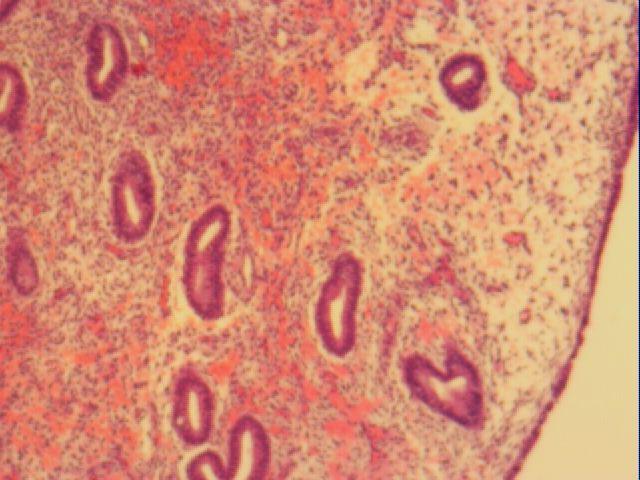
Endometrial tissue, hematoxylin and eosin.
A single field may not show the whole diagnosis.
Impression: normal proliferative endometrium.